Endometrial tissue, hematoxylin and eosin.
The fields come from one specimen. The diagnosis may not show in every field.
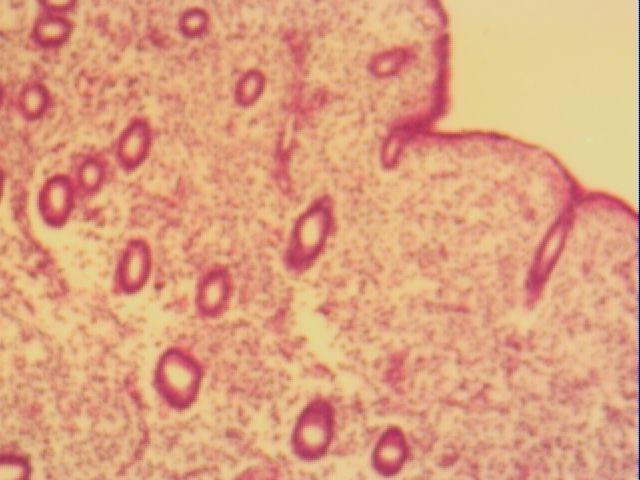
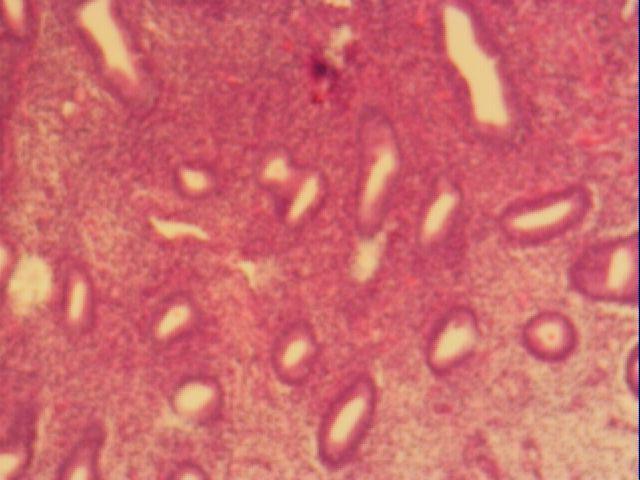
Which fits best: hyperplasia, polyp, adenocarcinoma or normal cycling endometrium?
Polyp.